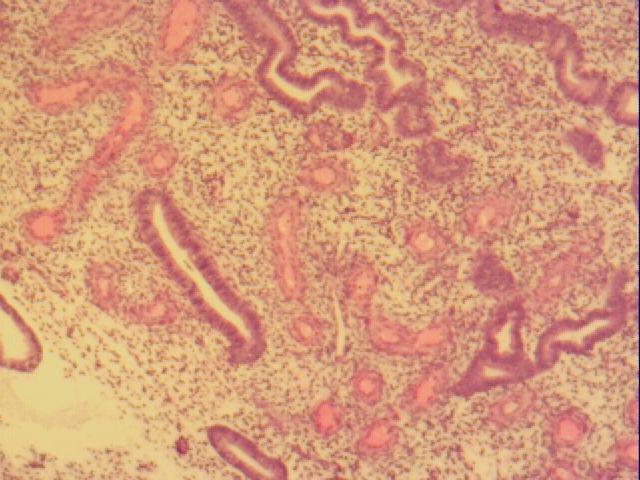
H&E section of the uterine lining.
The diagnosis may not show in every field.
Diagnosis: secretory-phase endometrium.